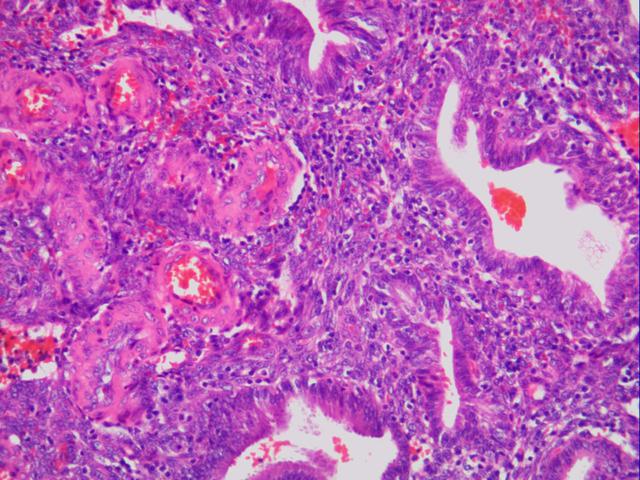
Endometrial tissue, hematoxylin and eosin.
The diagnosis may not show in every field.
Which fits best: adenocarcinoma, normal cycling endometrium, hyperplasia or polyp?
Polyp.